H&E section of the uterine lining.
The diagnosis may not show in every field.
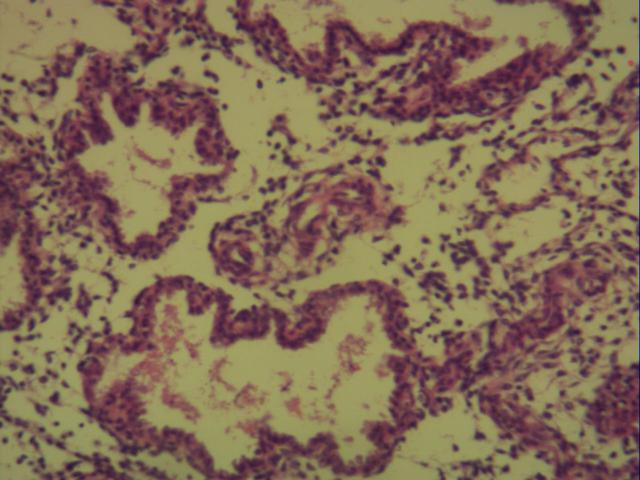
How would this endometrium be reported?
Secretory-phase endometrium.